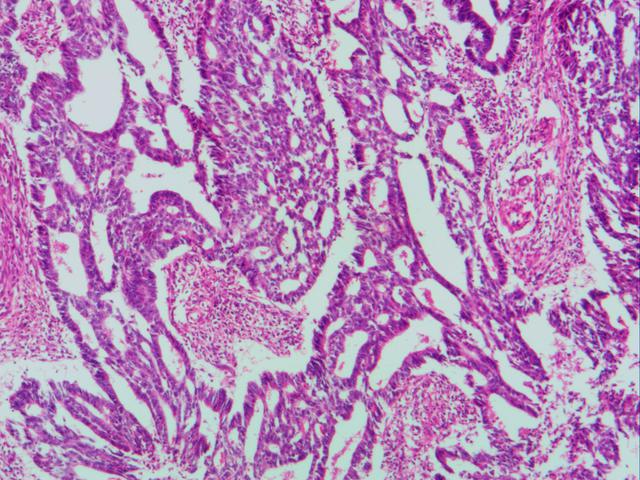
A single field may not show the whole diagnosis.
Endometrium, H&E.
Appearances are of adenocarcinoma of the endometrium.